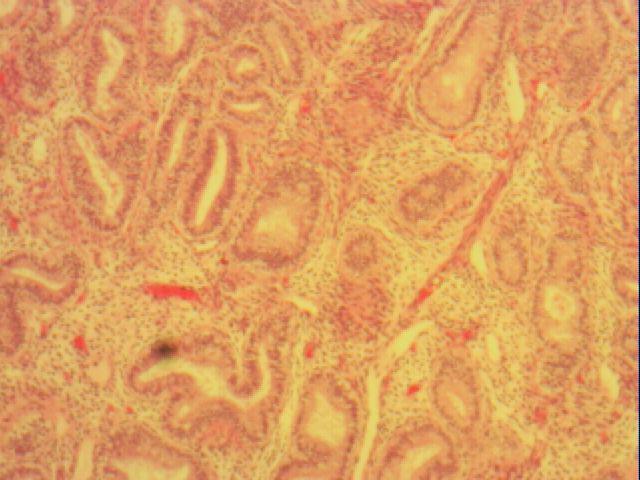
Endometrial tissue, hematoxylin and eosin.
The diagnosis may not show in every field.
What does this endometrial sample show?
Endometrial polyp.